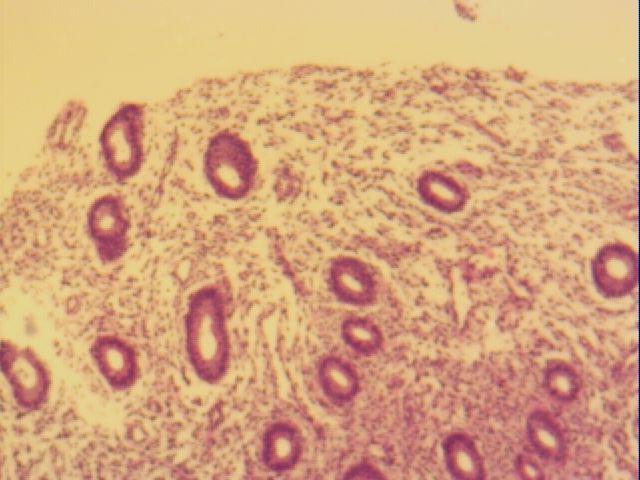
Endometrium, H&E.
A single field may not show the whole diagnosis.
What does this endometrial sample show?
Proliferative-phase endometrium.